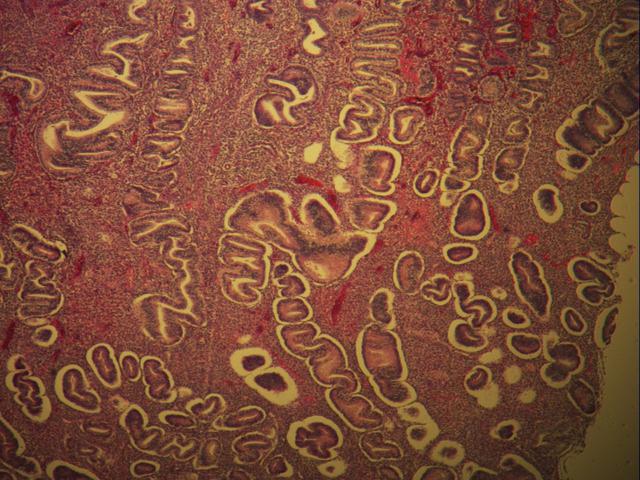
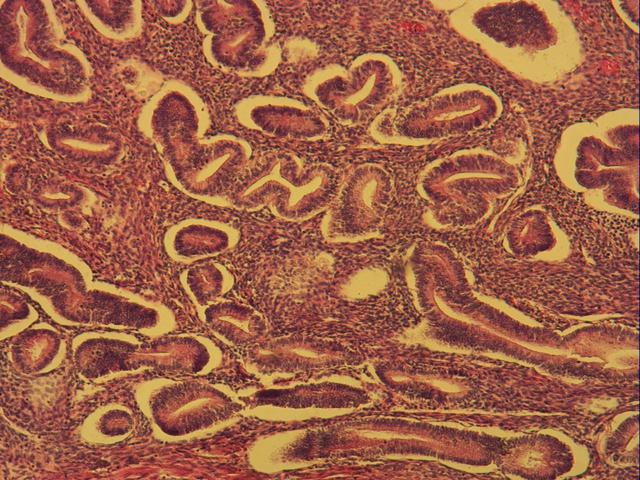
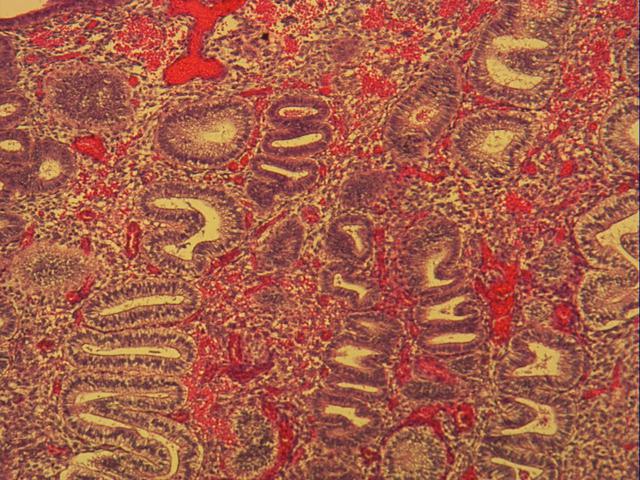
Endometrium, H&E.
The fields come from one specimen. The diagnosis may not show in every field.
Appearances are of normal proliferative endometrium.